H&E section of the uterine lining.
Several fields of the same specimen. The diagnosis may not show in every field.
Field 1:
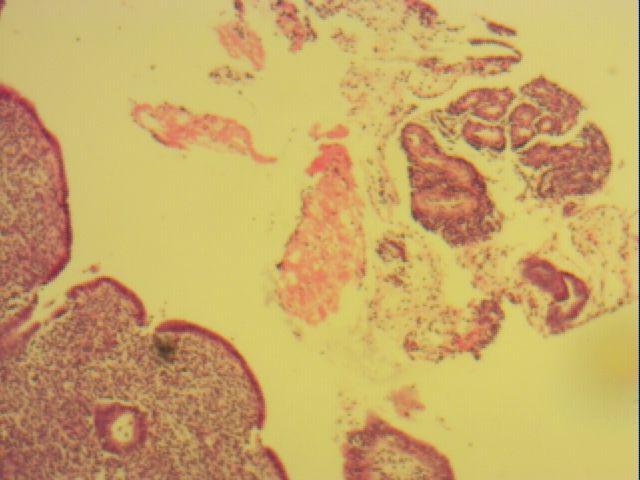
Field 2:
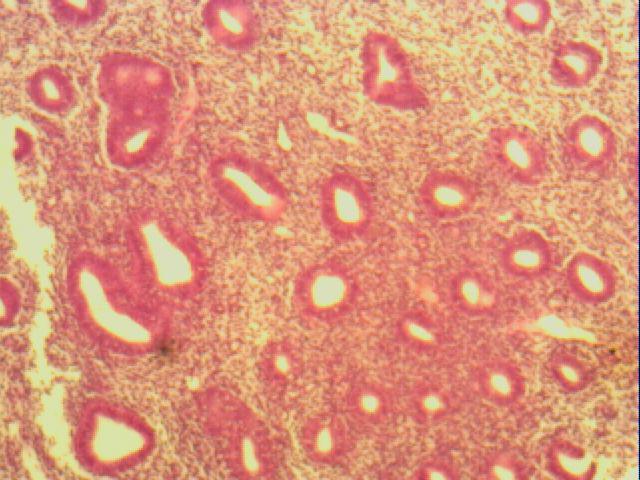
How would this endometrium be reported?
Endometrial polyp.